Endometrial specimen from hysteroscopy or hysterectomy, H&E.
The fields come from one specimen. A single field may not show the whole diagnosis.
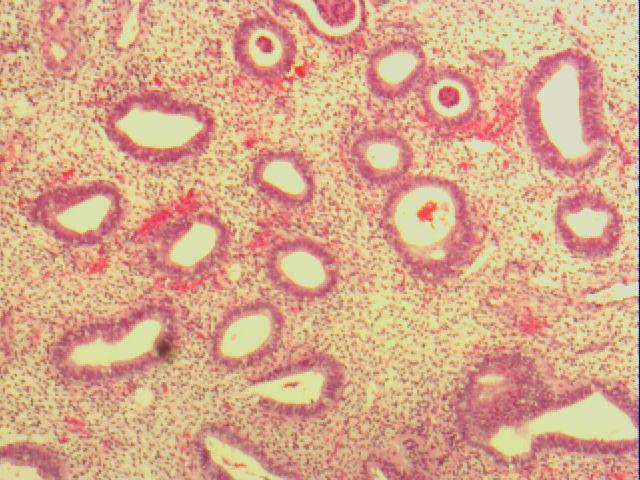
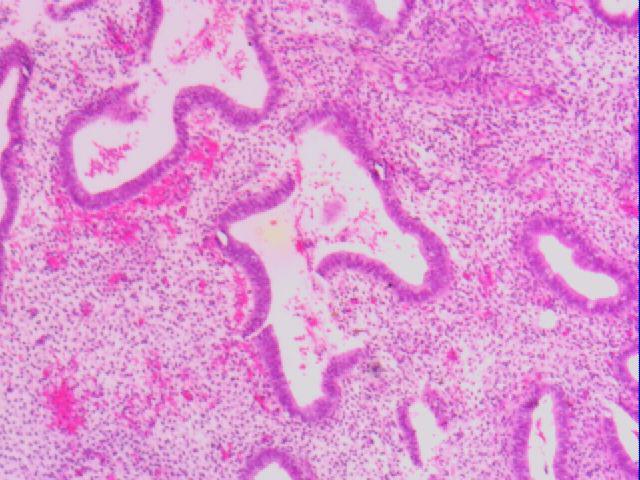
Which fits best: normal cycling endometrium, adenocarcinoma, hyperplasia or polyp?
Normal cycling endometrium.
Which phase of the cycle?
Proliferative.